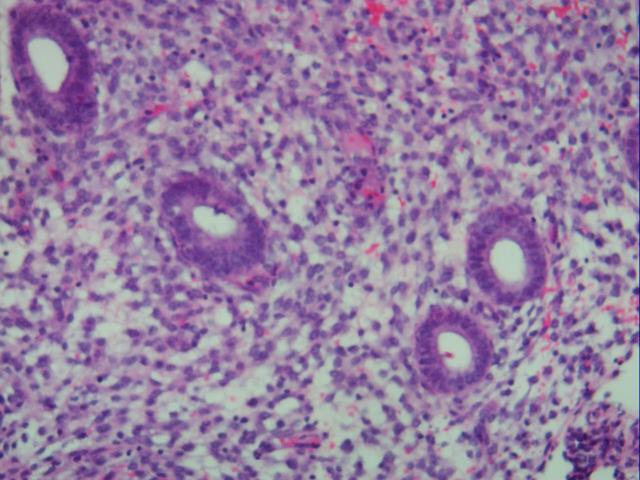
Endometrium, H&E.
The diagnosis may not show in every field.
Impression: normal endometrium, proliferative (follicular) phase.